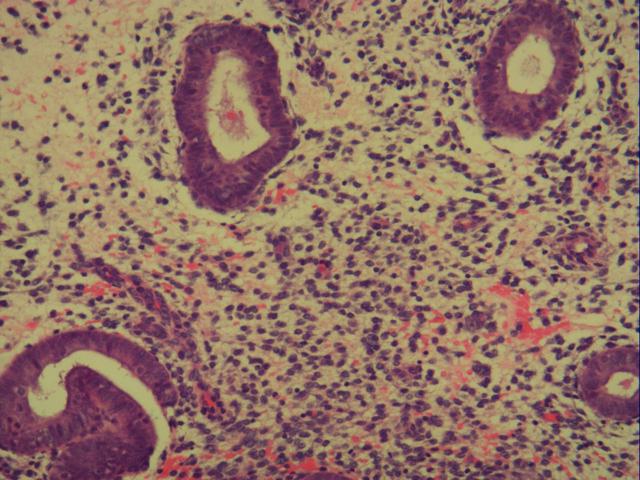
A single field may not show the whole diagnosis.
Endometrial tissue, hematoxylin and eosin.
The findings are those of normal endometrium, proliferative (follicular) phase.